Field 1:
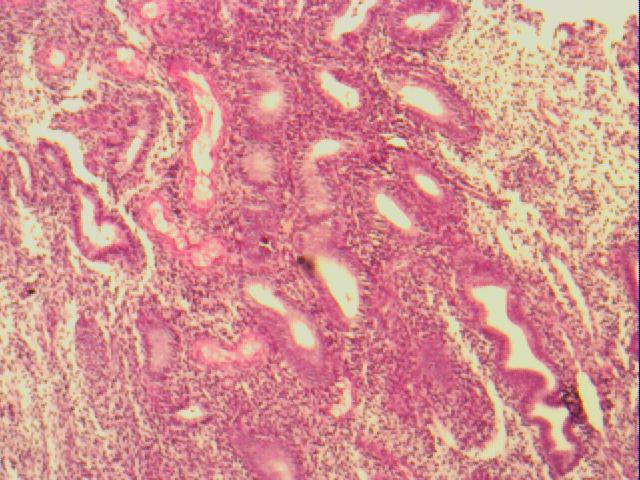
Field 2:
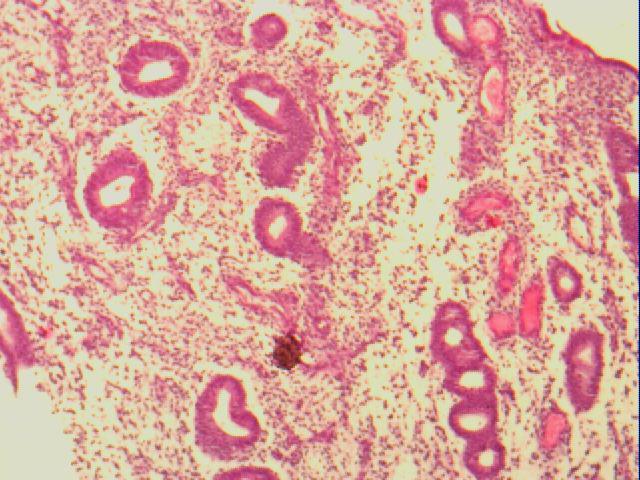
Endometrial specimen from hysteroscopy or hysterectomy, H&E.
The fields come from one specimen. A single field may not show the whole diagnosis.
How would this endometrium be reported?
Benign endometrial polyp.